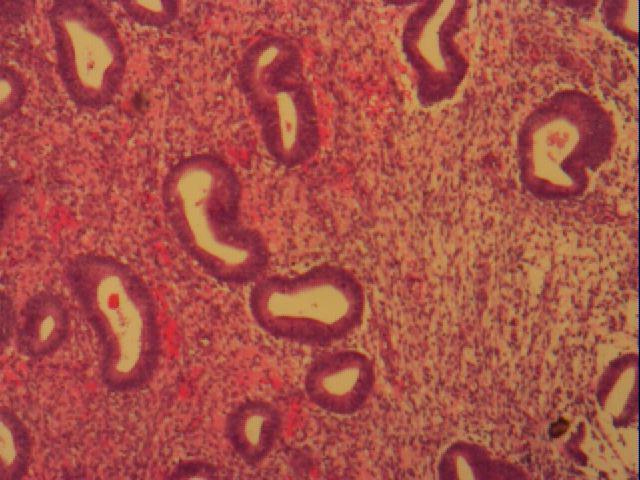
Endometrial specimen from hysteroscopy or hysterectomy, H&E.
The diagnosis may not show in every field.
Impression: benign endometrial polyp.